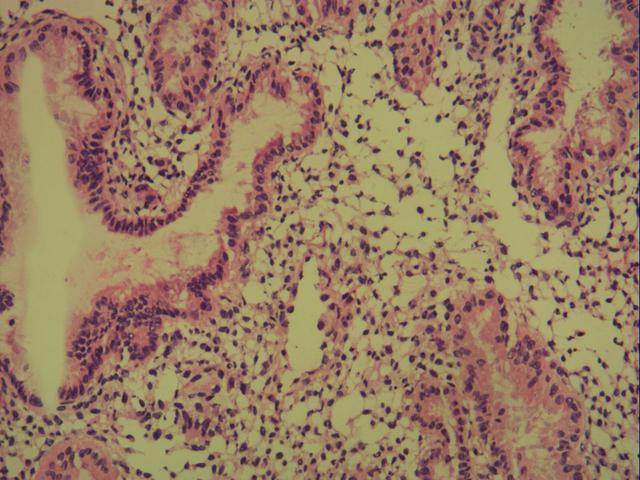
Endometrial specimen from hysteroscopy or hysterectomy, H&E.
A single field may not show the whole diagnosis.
Impression: normal secretory endometrium.